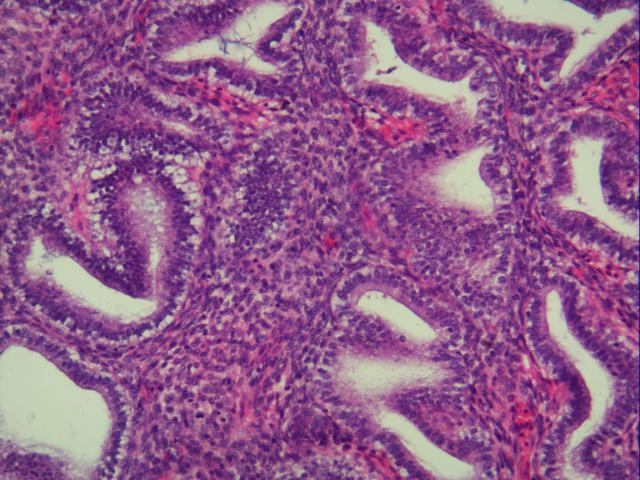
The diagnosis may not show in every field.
Endometrial specimen from hysteroscopy or hysterectomy, H&E.
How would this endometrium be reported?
Normal secretory endometrium.